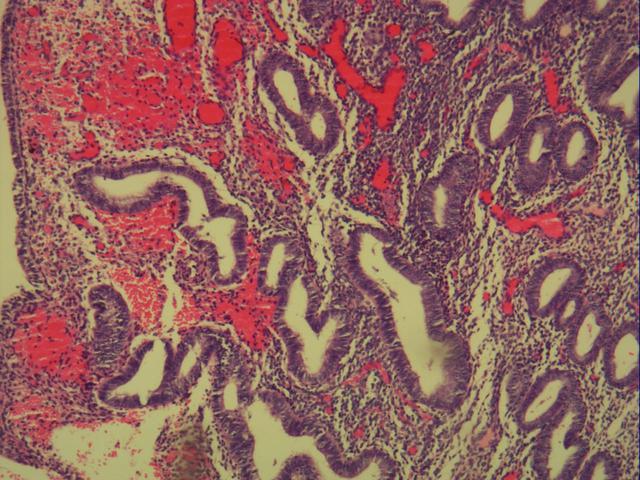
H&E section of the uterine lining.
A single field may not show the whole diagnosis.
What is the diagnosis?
Normal proliferative endometrium.